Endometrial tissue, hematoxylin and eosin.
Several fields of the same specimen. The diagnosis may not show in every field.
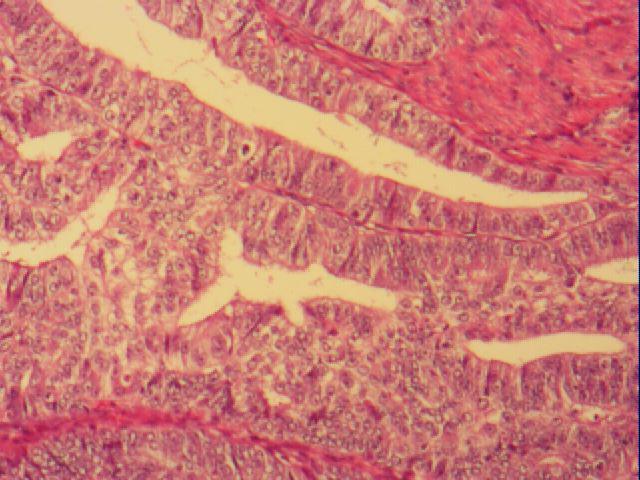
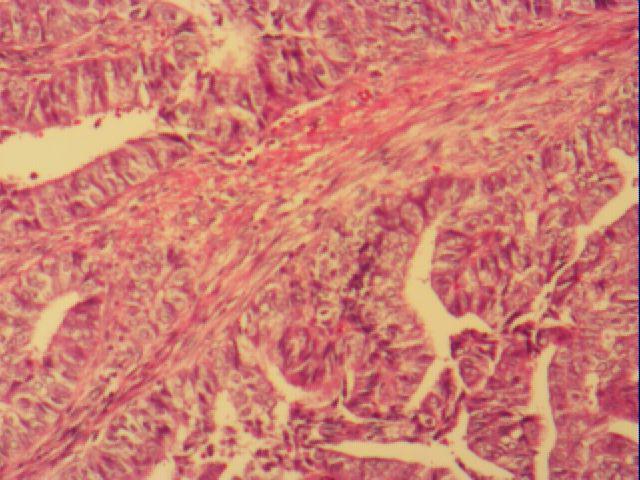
Diagnosis: endometrial adenocarcinoma.